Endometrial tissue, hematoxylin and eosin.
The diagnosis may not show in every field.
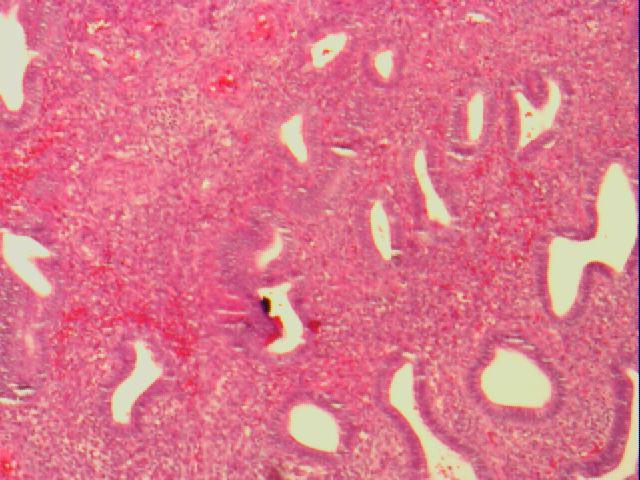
Diagnosis: benign endometrial polyp.